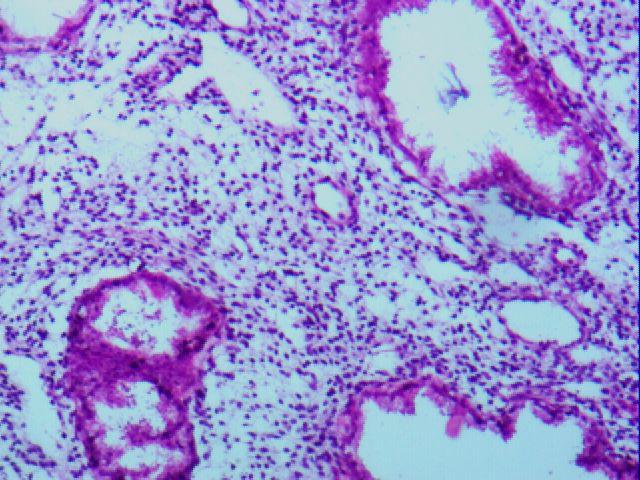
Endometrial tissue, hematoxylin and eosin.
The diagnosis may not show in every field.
Diagnosis: secretory-phase endometrium.